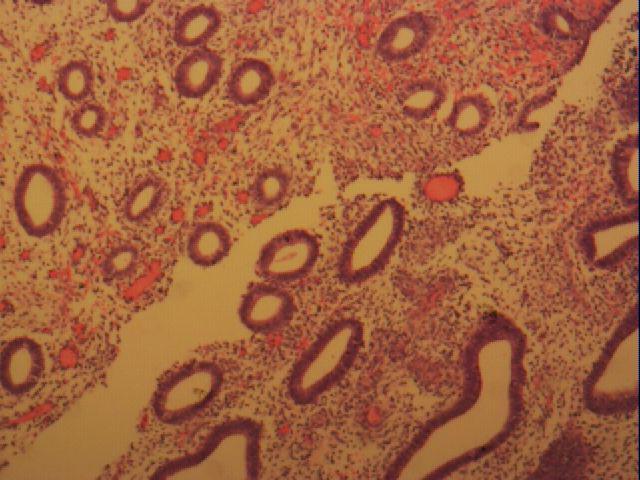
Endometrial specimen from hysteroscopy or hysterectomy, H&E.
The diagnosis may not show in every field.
The tissue shows normal proliferative endometrium.